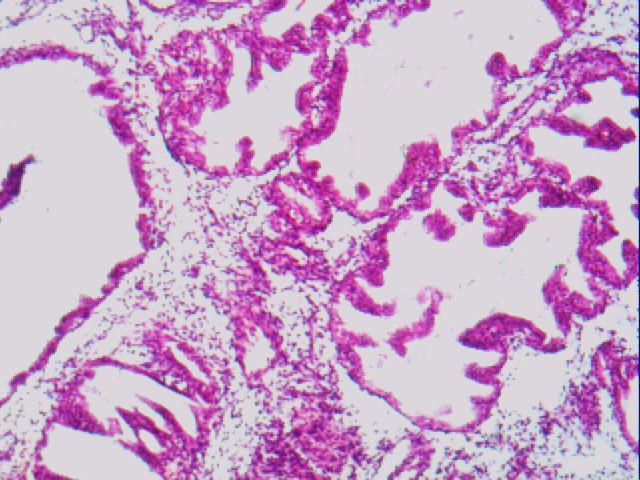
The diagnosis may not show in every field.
H&E section of the uterine lining.
Appearances are of secretory-phase endometrium.